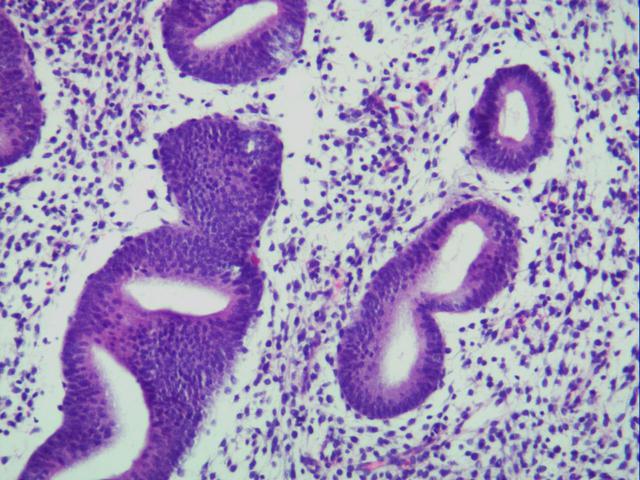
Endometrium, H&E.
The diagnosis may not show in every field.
Appearances are of normal endometrium, proliferative (follicular) phase.